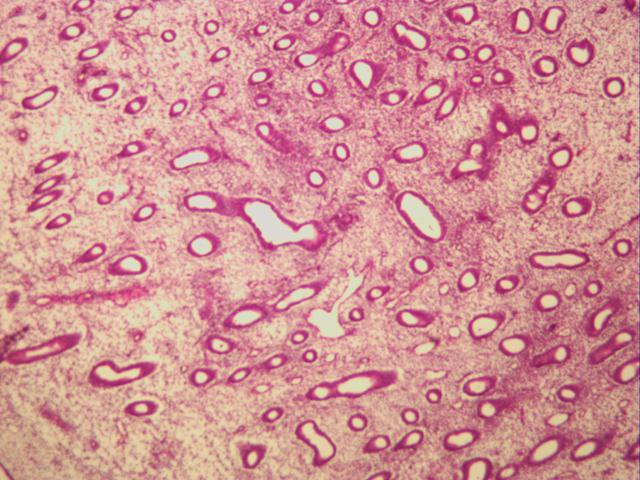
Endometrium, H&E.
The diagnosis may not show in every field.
The findings are those of proliferative-phase endometrium.